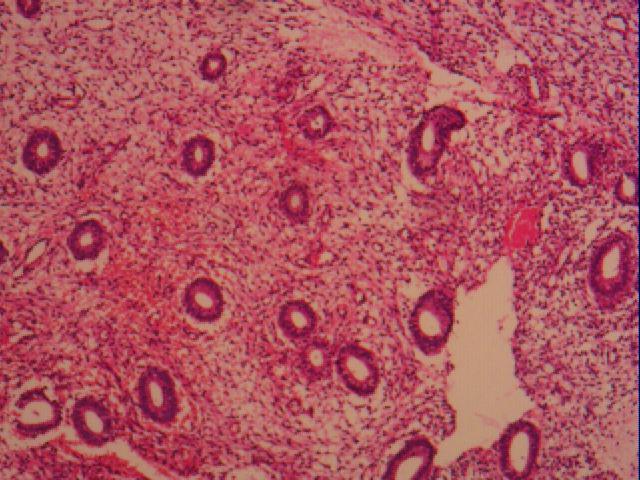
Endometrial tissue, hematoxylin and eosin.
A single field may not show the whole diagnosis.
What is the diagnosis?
Proliferative-phase endometrium.